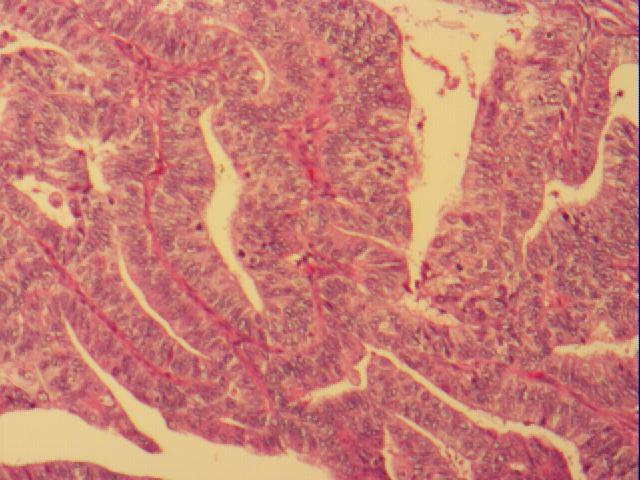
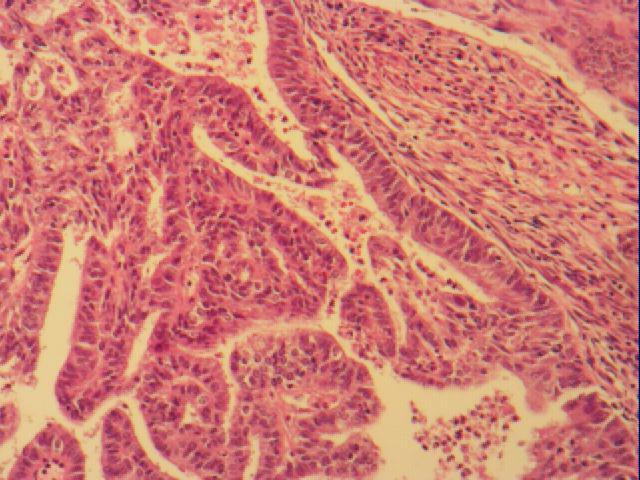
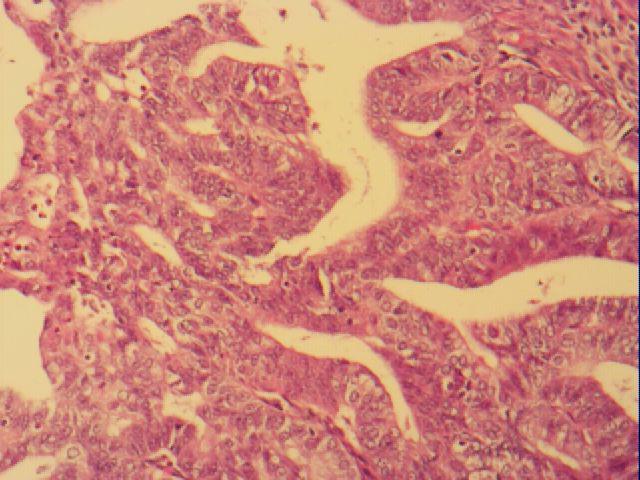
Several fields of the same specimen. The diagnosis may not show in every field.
Endometrial specimen from hysteroscopy or hysterectomy, H&E.
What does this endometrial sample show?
Endometrial adenocarcinoma.